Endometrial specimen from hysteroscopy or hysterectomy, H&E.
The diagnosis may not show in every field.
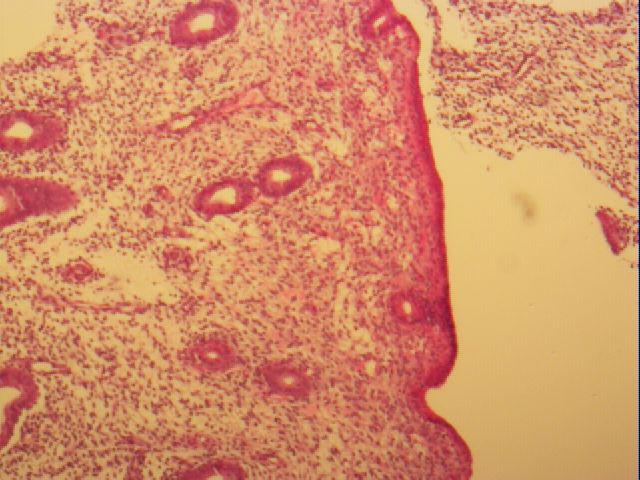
Impression: normal endometrium, proliferative (follicular) phase.